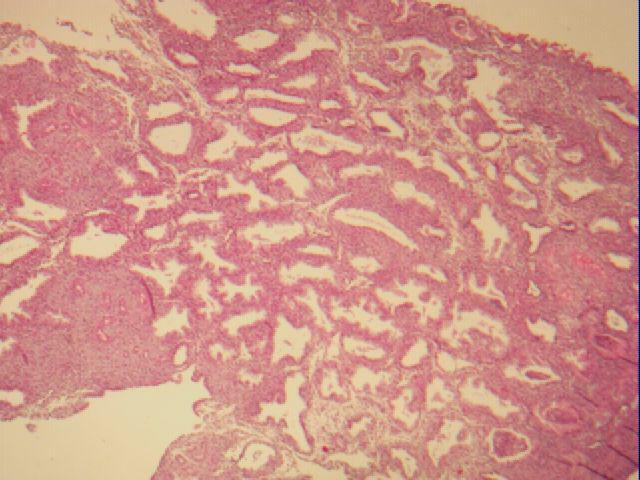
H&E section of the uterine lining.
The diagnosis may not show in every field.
Diagnosis: normal endometrium, secretory (luteal) phase.